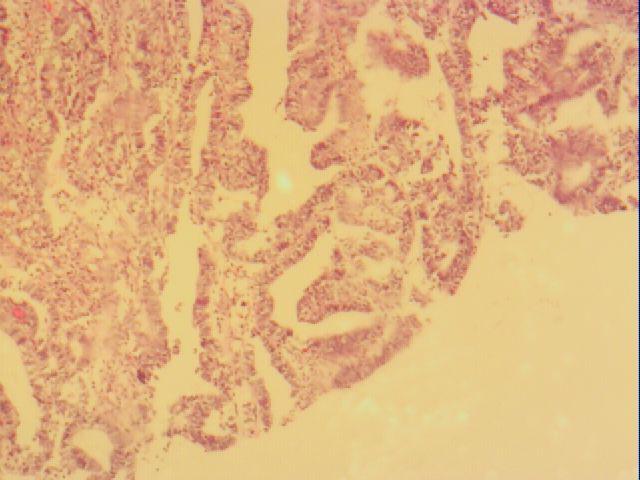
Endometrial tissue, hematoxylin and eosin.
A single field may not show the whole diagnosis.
Diagnosis: adenocarcinoma of the endometrium.